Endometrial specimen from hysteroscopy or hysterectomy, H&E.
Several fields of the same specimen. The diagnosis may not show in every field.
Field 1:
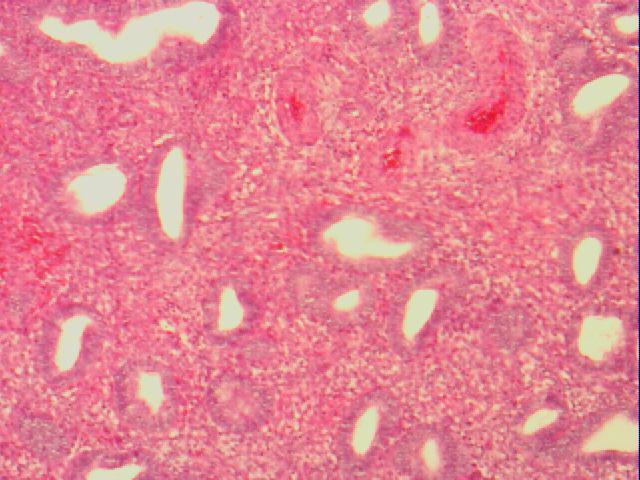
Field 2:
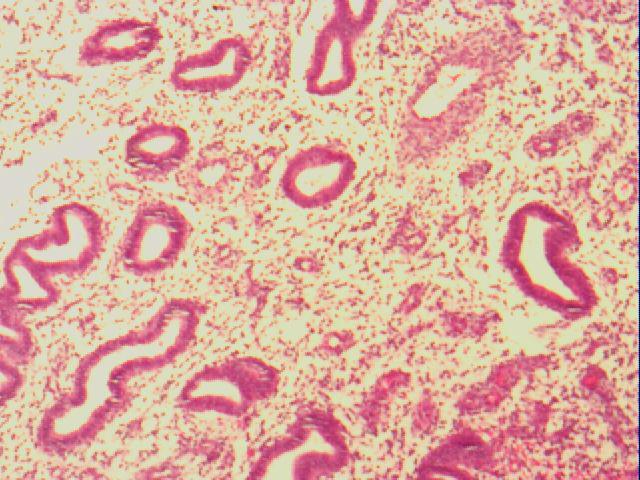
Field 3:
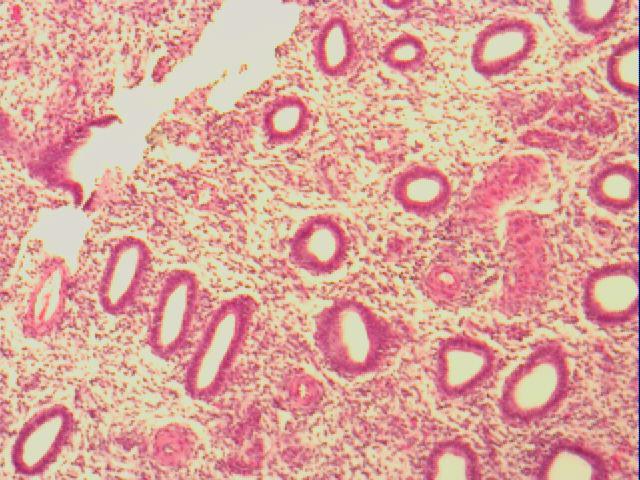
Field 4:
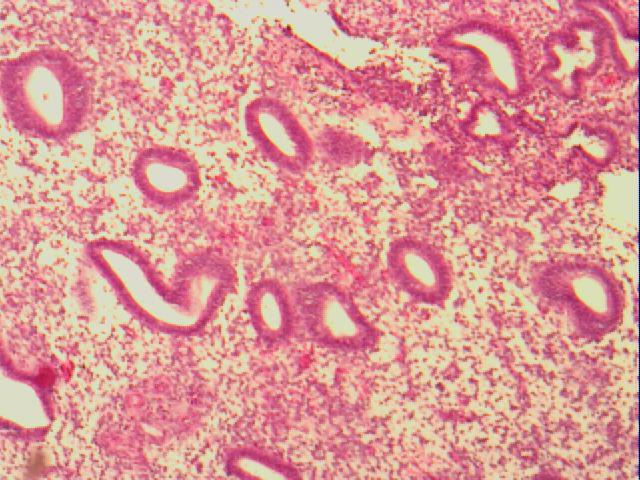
The tissue shows a benign endometrial polyp.